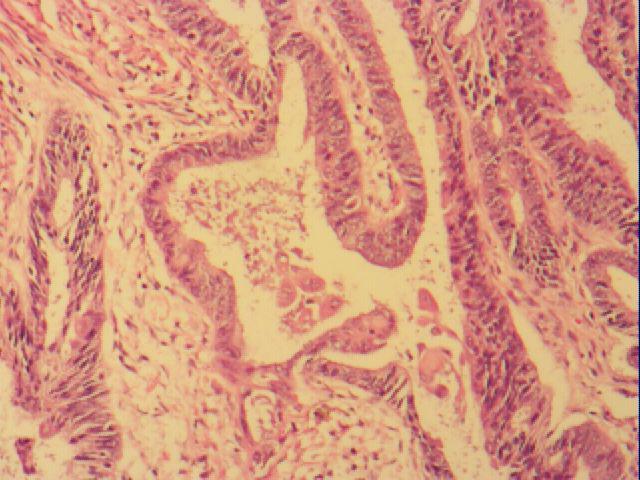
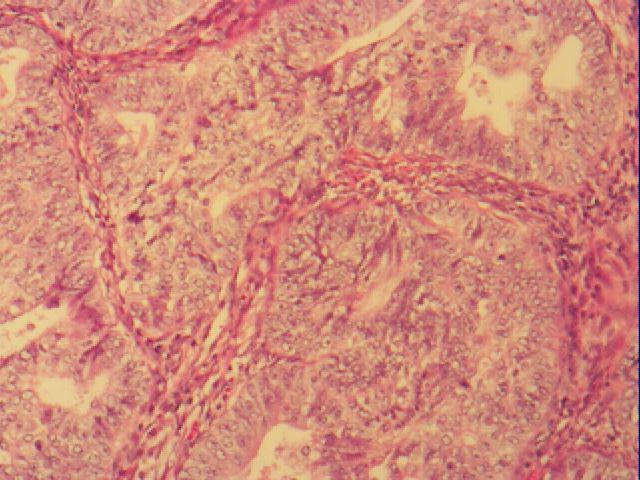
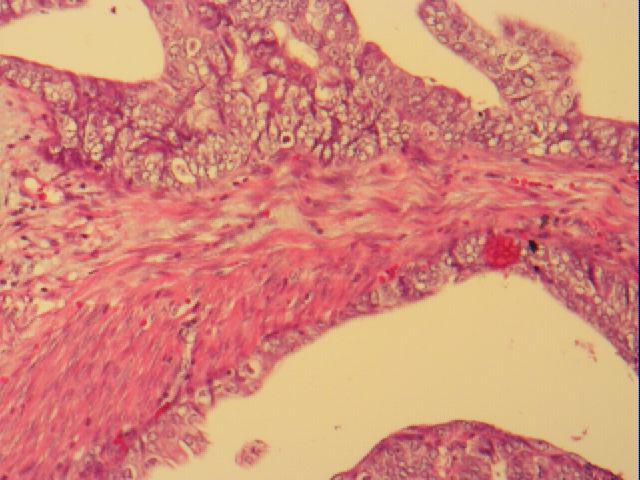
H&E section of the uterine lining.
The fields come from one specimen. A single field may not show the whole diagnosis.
Diagnosis: endometrial adenocarcinoma.